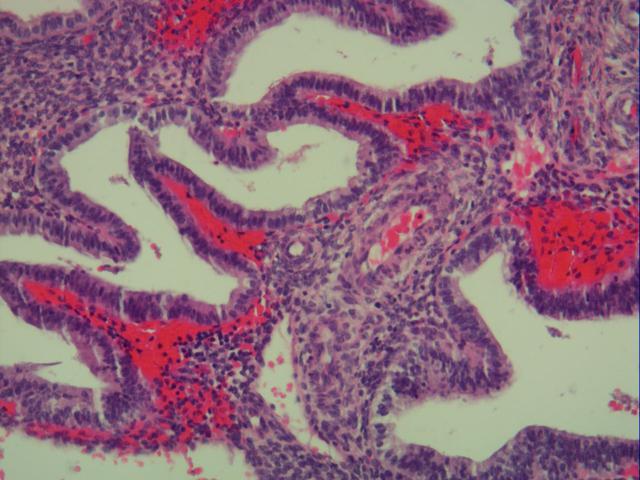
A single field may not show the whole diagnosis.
H&E section of the uterine lining.
The findings are those of normal endometrium, secretory (luteal) phase.